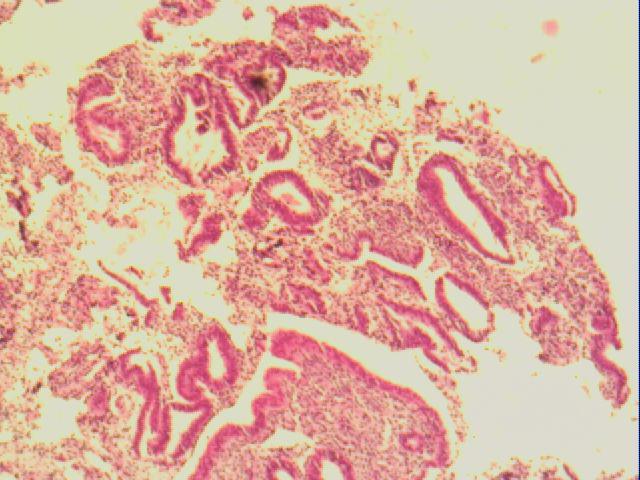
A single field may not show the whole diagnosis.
H&E section of the uterine lining.
The findings are those of normal endometrium, proliferative (follicular) phase.